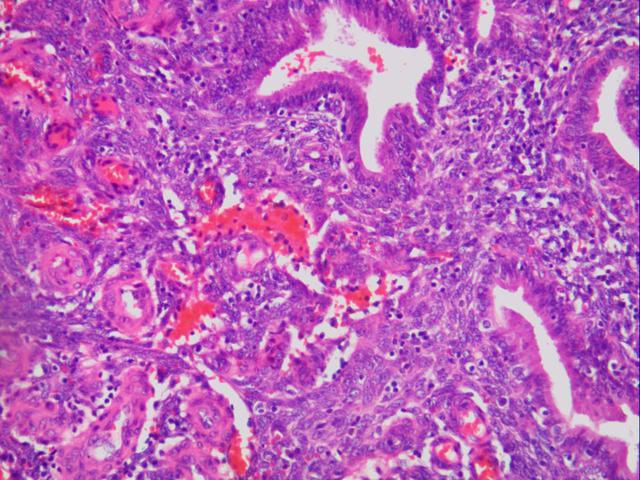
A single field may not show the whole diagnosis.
H&E section of the uterine lining.
Impression: benign endometrial polyp.